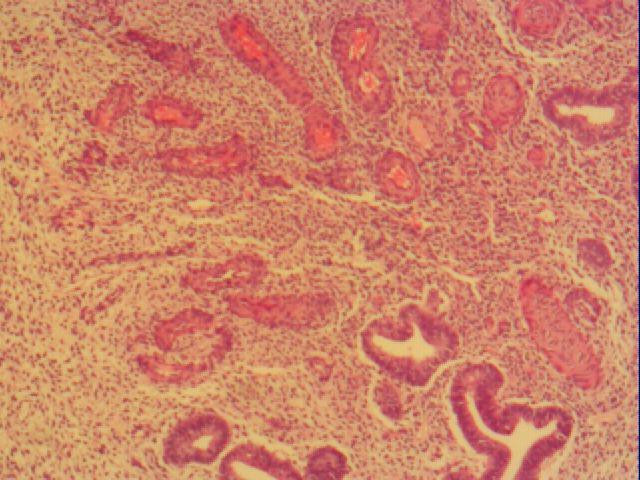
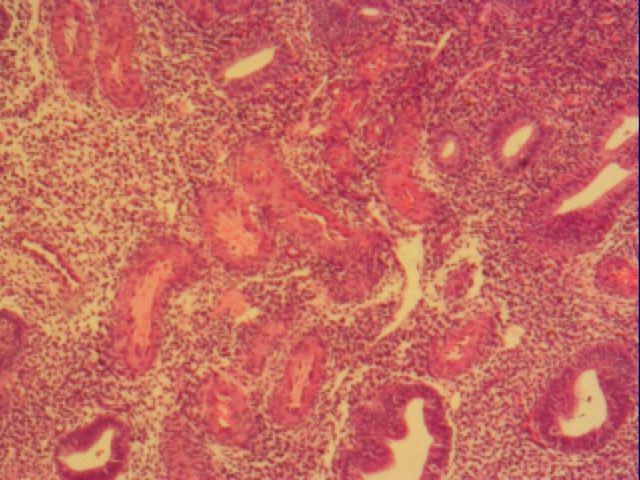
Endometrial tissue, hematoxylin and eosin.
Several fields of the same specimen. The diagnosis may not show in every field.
The findings are those of an endometrial polyp.